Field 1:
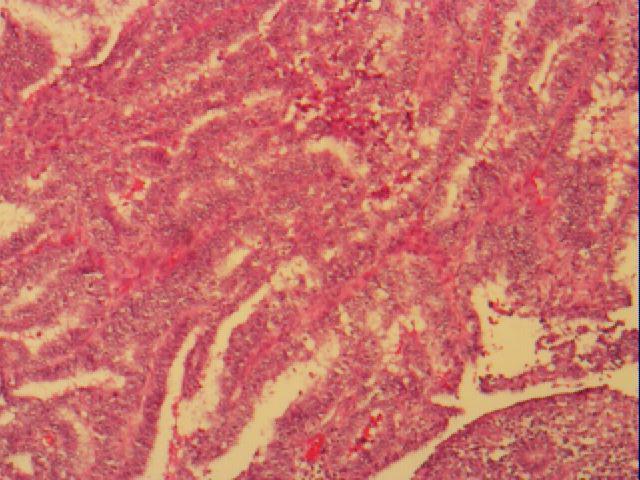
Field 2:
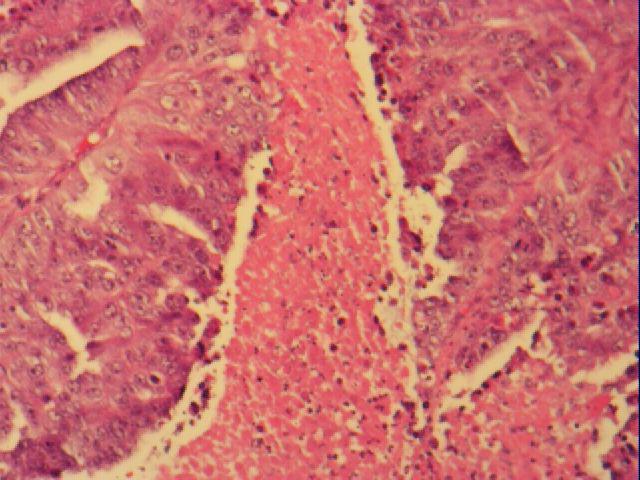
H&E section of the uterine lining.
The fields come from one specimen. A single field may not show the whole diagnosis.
The tissue shows endometrial adenocarcinoma.